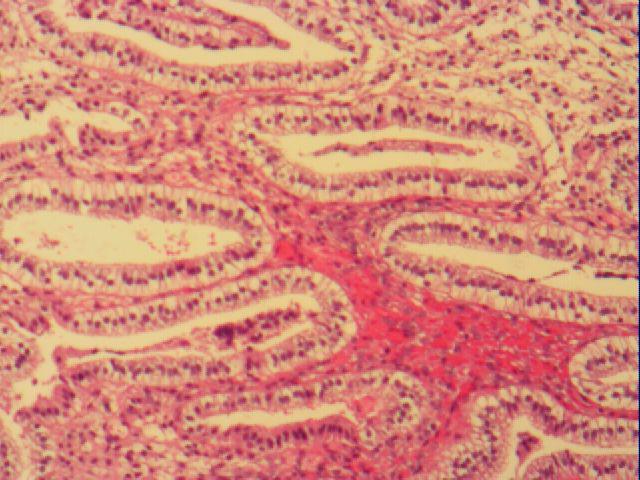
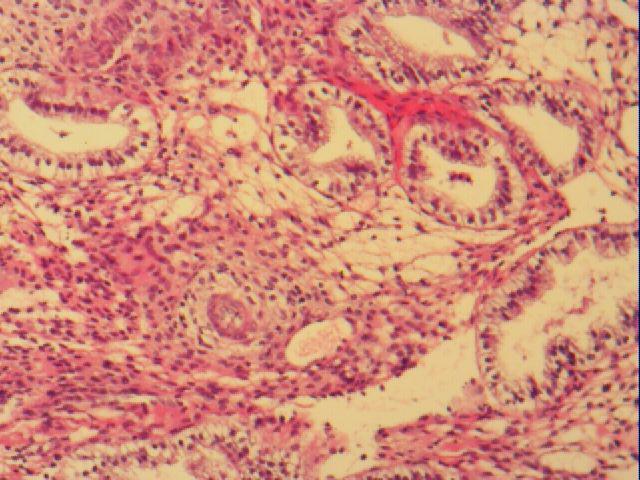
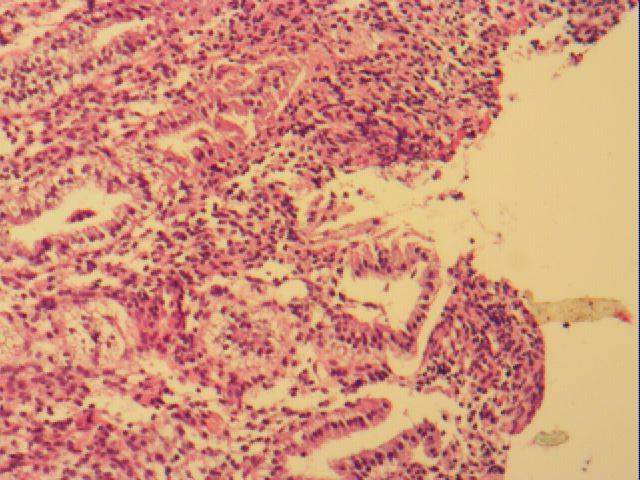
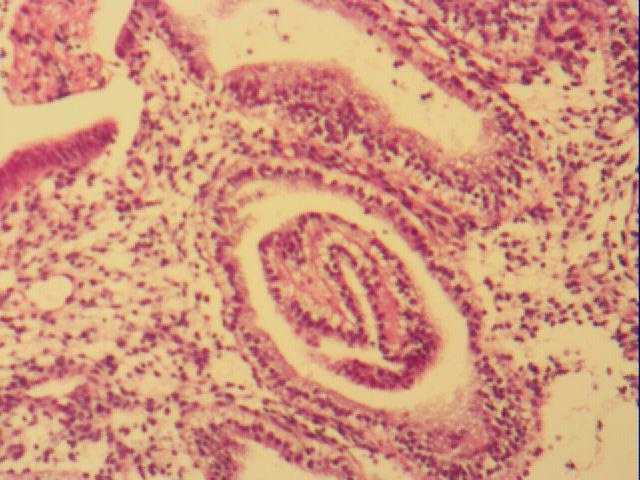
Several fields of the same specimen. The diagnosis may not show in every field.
Endometrium, H&E.
The tissue shows normal endometrium, secretory (luteal) phase.